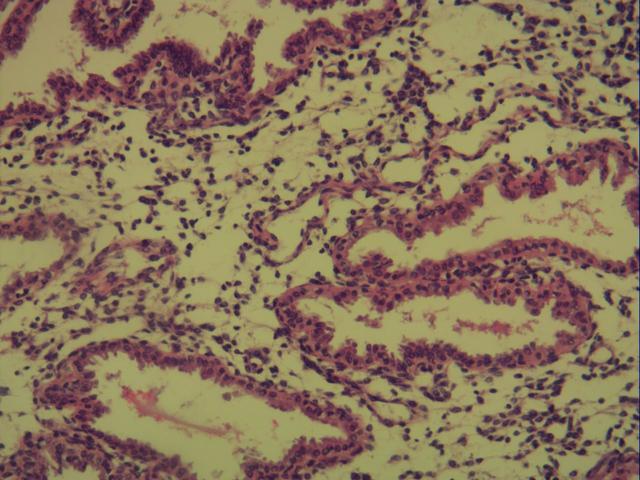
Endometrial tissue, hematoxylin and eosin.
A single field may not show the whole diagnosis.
Appearances are of normal secretory endometrium.